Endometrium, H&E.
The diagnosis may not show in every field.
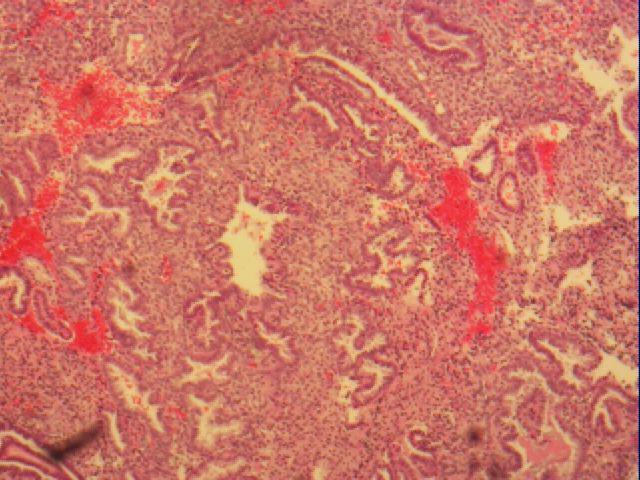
Diagnosis: normal secretory endometrium.